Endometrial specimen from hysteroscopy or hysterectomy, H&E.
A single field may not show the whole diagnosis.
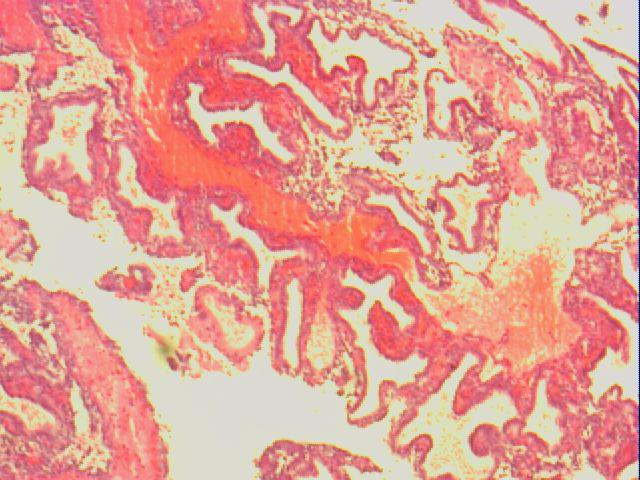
Diagnosis: normal endometrium, secretory (luteal) phase.